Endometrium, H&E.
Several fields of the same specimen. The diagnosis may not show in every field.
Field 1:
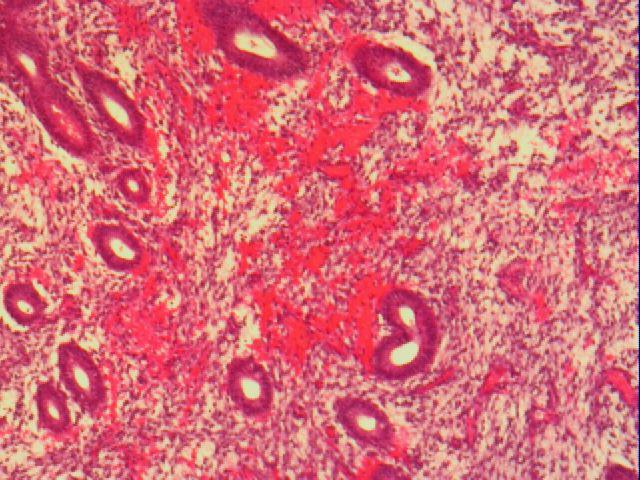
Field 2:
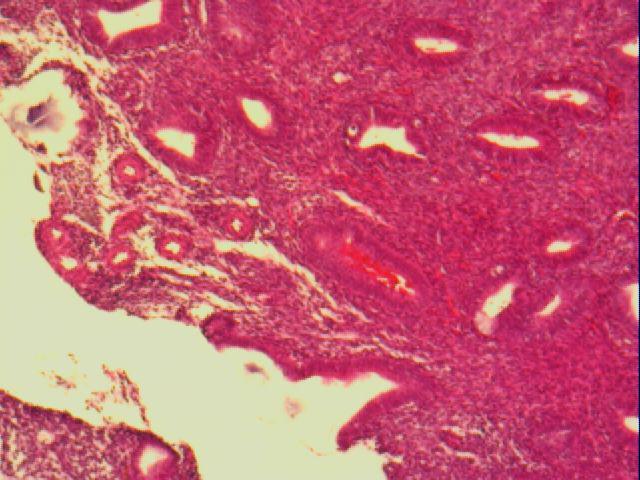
Appearances are of a benign endometrial polyp.